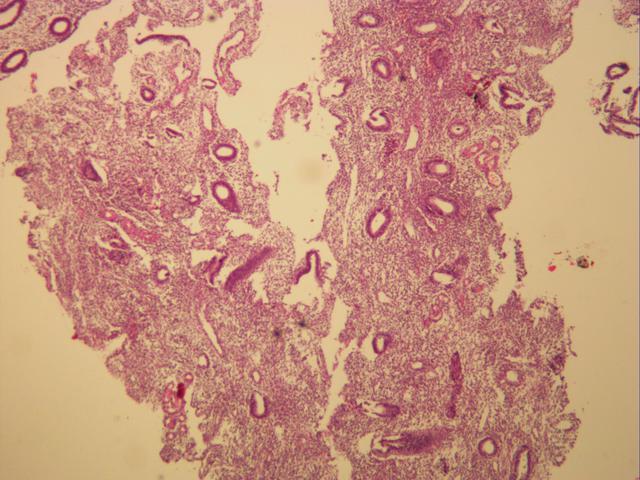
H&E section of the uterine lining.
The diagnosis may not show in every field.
Diagnosis: normal endometrium, proliferative (follicular) phase.